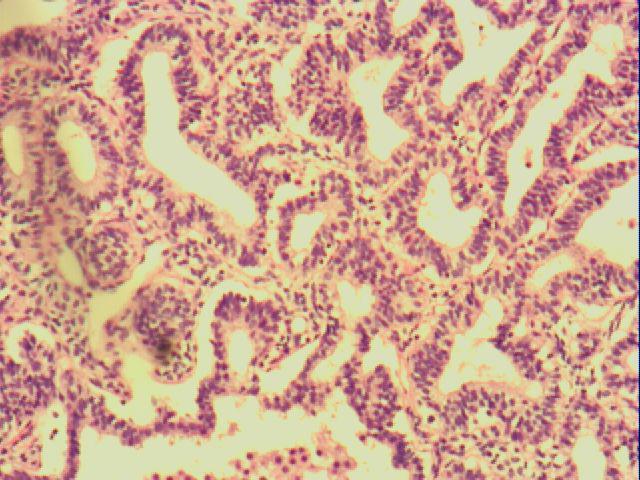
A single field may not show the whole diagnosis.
Endometrial tissue, hematoxylin and eosin.
Impression: complex endometrial hyperplasia.